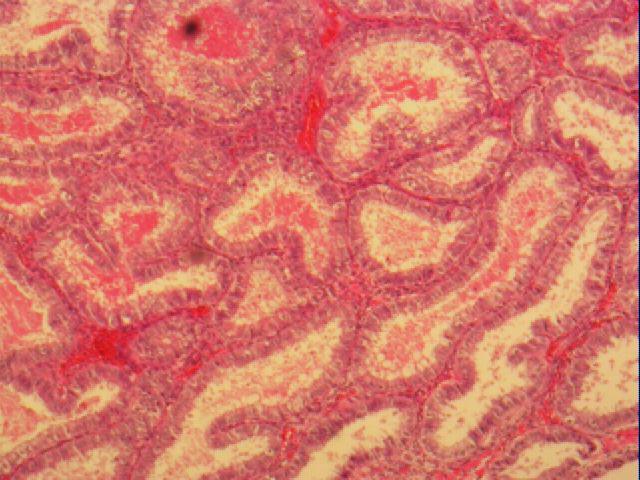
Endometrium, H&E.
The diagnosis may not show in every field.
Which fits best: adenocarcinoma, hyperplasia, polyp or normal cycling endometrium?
Normal cycling endometrium.
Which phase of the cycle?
Secretory.